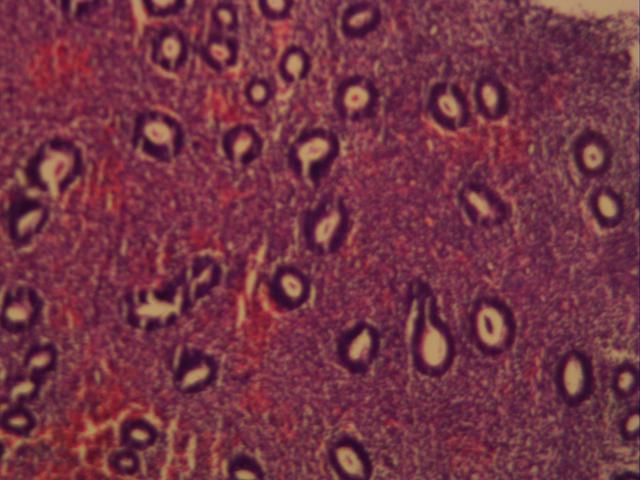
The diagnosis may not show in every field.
Endometrial specimen from hysteroscopy or hysterectomy, H&E.
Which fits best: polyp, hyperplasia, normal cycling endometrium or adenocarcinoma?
Normal cycling endometrium.
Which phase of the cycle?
Proliferative.